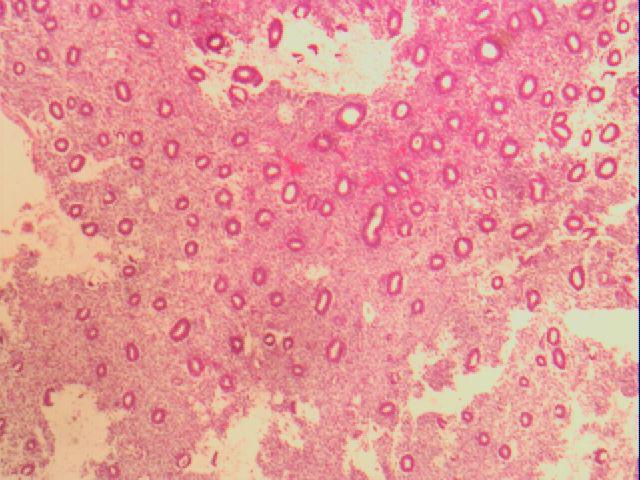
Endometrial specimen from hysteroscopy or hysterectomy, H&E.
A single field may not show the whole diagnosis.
The findings are those of an endometrial polyp.